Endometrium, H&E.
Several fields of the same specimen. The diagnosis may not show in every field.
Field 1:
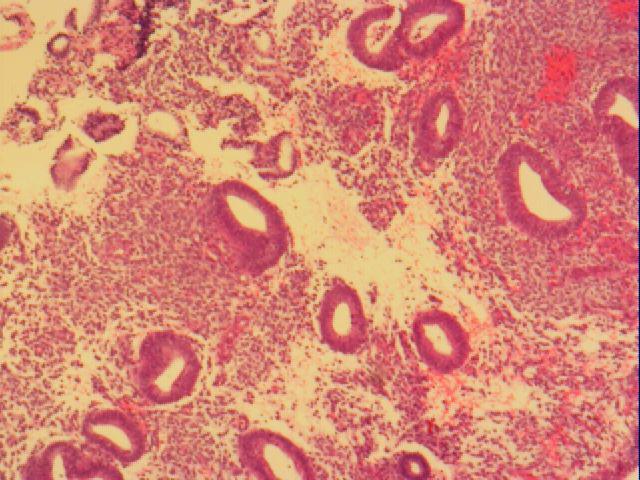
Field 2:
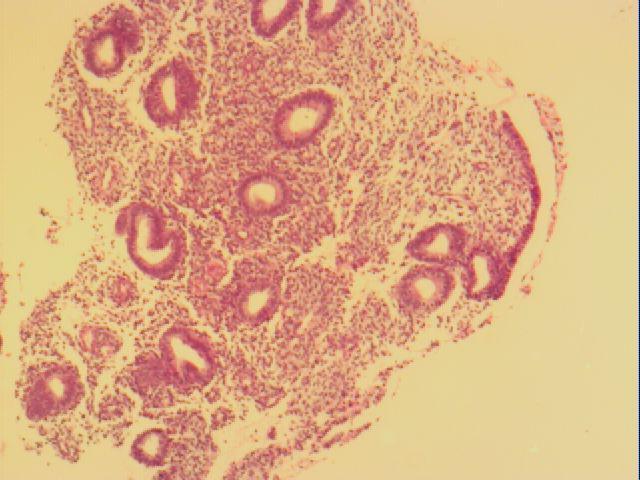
Appearances are of proliferative-phase endometrium.